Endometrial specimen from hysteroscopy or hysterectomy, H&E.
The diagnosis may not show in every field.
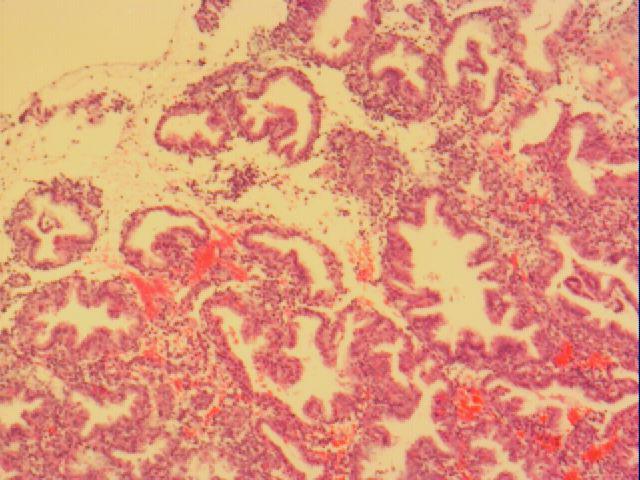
Impression: secretory-phase endometrium.